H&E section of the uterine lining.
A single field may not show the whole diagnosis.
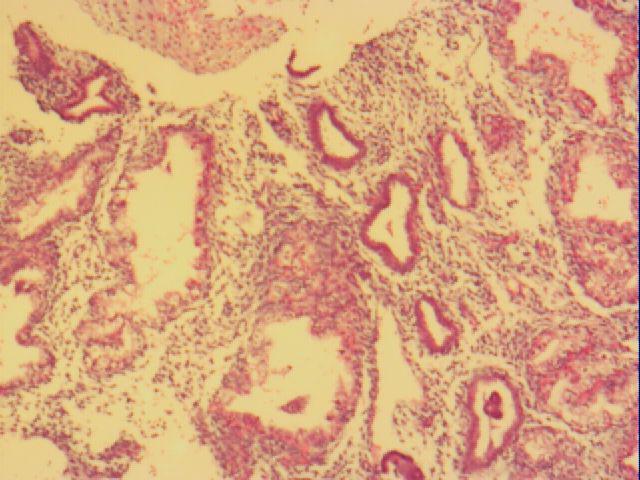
Diagnosis: normal endometrium, secretory (luteal) phase.